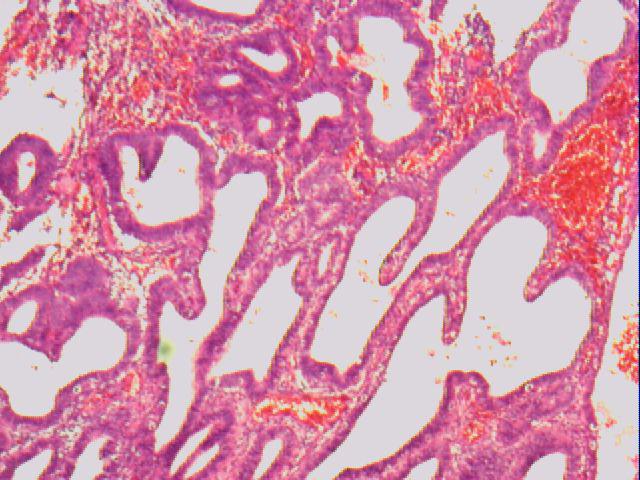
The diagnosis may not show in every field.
Endometrial specimen from hysteroscopy or hysterectomy, H&E.
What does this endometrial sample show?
Complex endometrial hyperplasia.